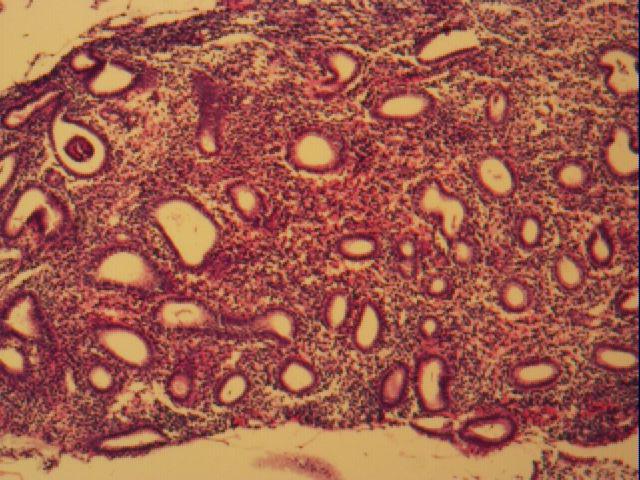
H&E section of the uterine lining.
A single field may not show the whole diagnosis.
Impression: normal proliferative endometrium.